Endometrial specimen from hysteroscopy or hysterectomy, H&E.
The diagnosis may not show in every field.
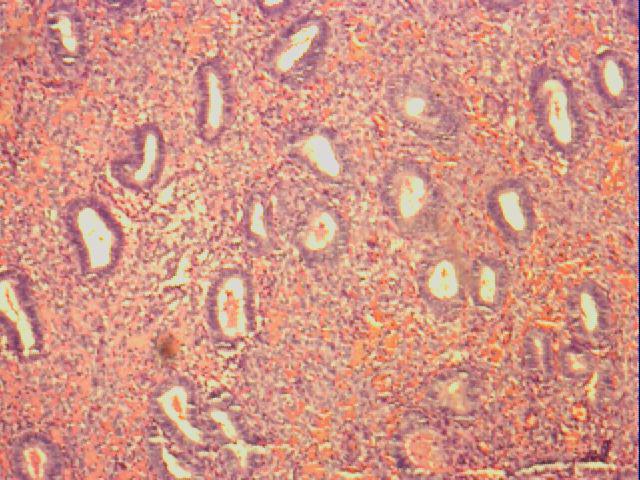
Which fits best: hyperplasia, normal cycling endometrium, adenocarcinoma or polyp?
Polyp.